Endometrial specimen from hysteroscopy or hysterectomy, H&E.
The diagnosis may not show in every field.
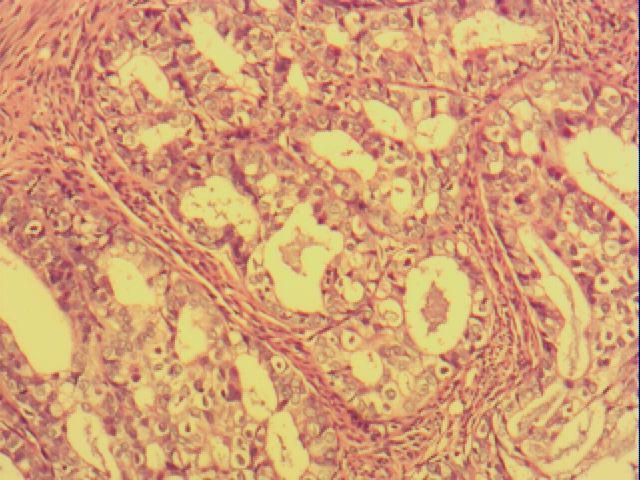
Appearances are of endometrial adenocarcinoma.